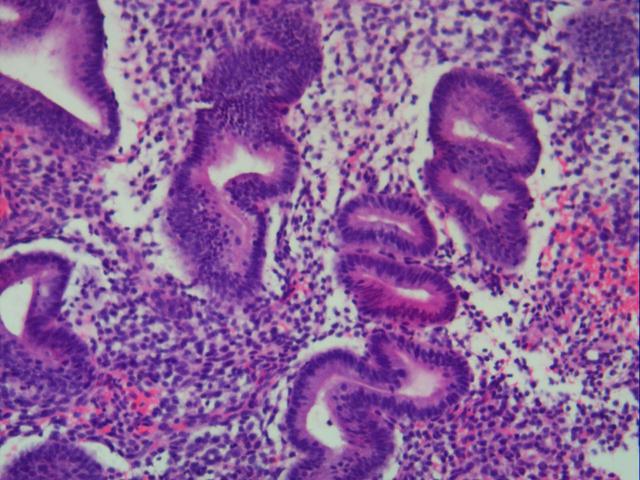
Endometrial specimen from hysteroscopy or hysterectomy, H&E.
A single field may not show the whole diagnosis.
Appearances are of normal proliferative endometrium.